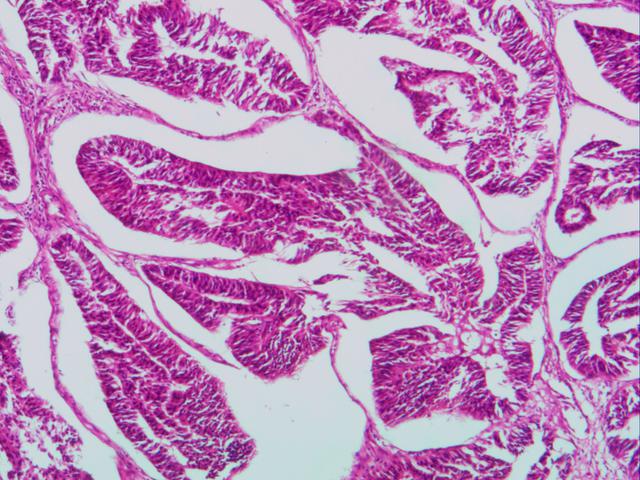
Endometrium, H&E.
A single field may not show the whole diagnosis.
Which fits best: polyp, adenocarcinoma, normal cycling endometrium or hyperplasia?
Adenocarcinoma.